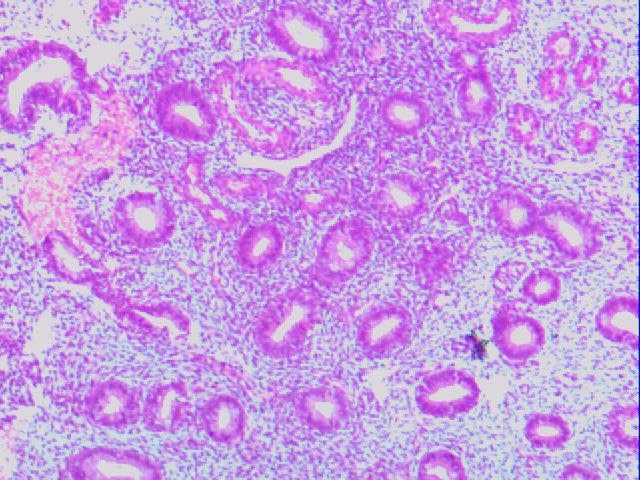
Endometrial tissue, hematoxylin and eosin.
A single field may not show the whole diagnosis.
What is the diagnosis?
Benign endometrial polyp.